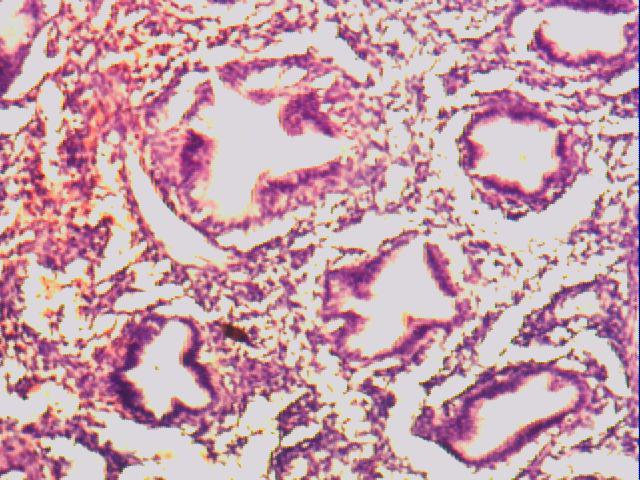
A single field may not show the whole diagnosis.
Endometrial specimen from hysteroscopy or hysterectomy, H&E.
The findings are those of normal secretory endometrium.